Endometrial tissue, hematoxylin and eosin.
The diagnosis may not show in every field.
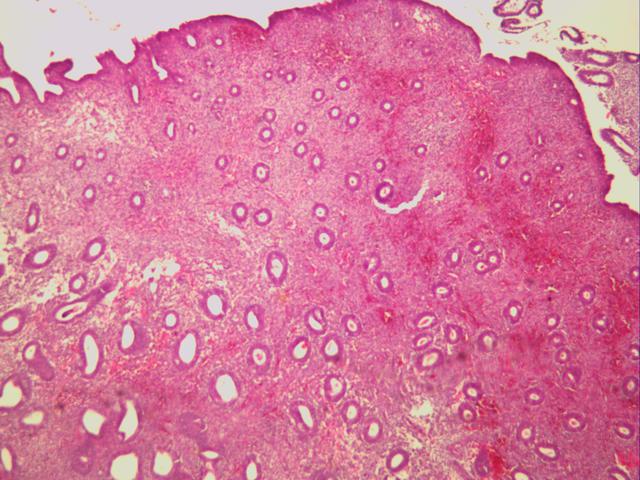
Diagnosis: normal endometrium, proliferative (follicular) phase.